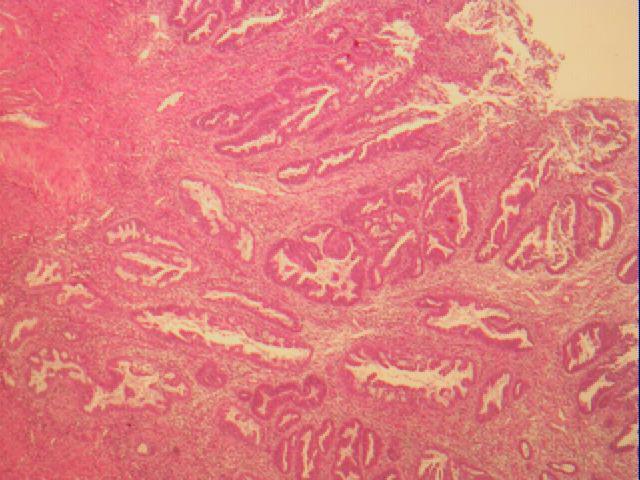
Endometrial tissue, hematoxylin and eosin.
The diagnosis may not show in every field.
The findings are those of adenocarcinoma of the endometrium.